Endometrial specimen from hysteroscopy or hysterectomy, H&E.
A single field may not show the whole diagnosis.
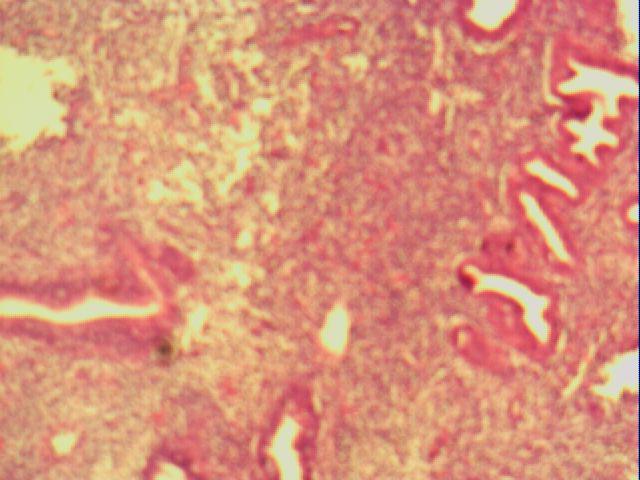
Impression: usual proliferative endometrium, not hyperplasia.